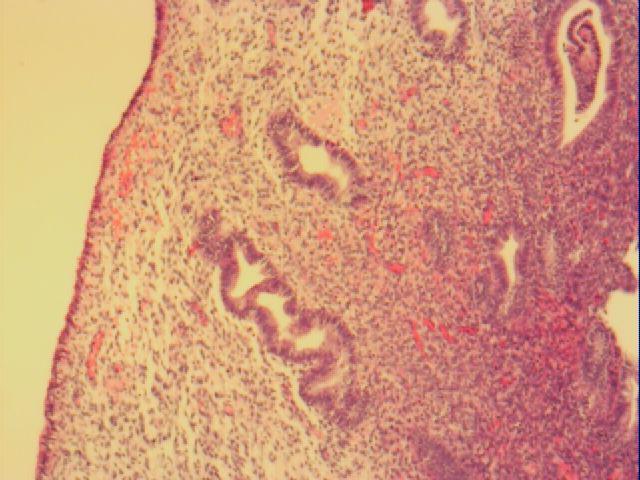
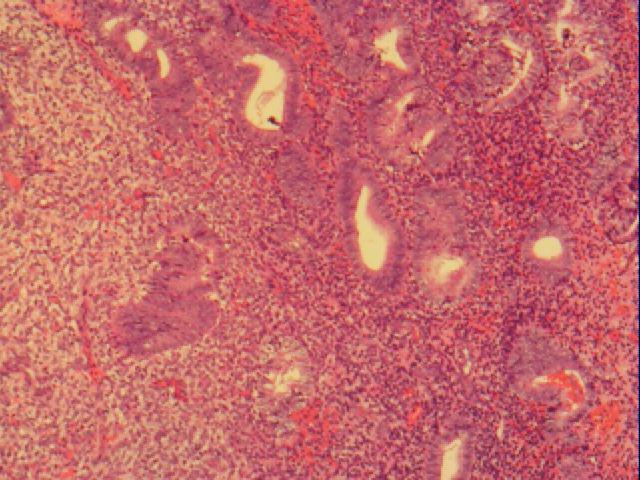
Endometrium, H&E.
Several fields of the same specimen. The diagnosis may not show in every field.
Impression: endometrial polyp.